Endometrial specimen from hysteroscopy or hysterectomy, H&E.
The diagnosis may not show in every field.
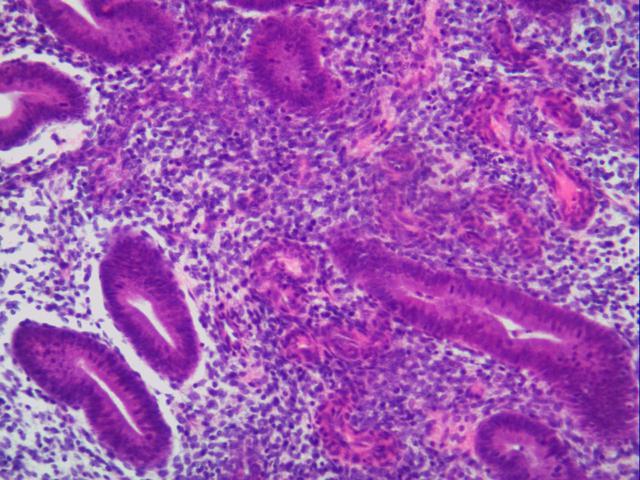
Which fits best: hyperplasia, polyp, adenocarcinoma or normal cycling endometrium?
Polyp.